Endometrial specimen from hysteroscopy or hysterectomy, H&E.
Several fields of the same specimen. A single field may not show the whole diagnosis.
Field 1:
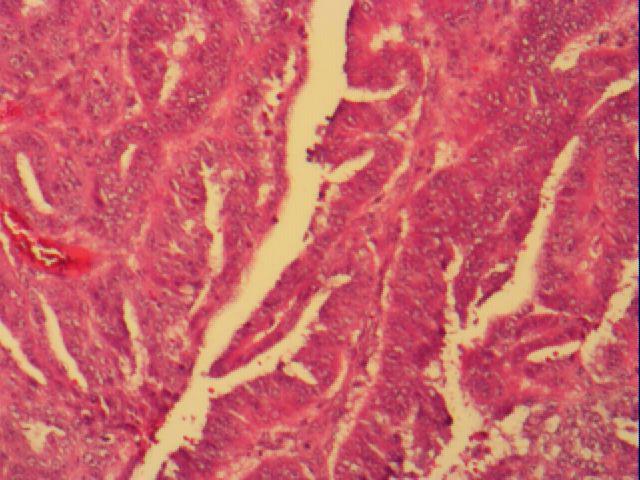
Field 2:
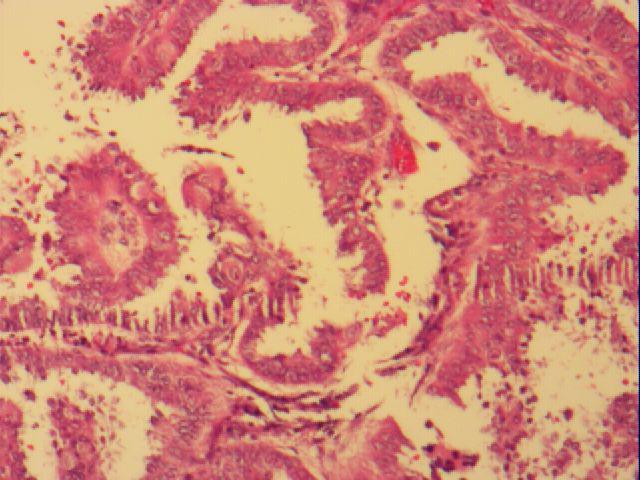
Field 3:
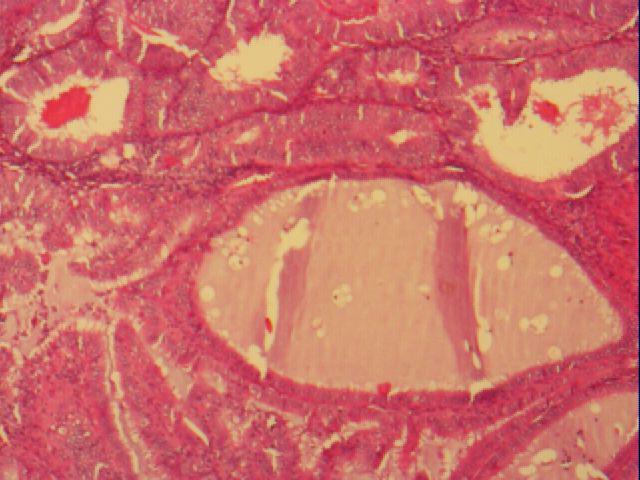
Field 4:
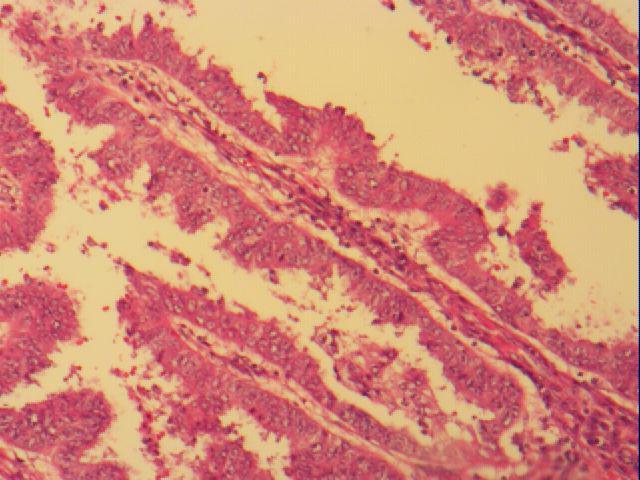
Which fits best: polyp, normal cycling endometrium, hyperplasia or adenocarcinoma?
Adenocarcinoma.